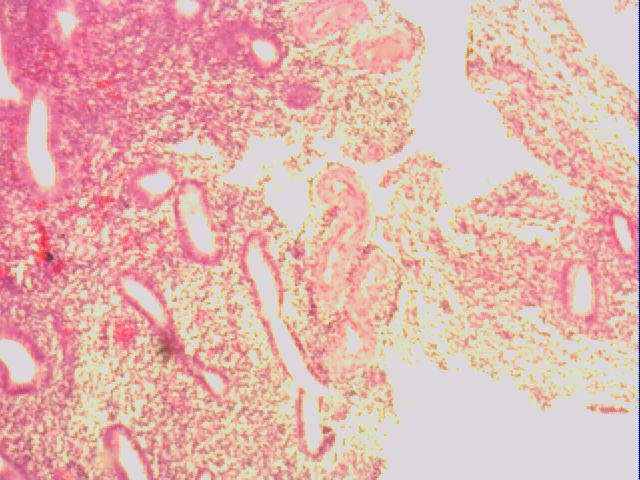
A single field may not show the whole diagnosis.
Endometrium, H&E.
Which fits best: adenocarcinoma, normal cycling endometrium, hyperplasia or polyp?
Polyp.